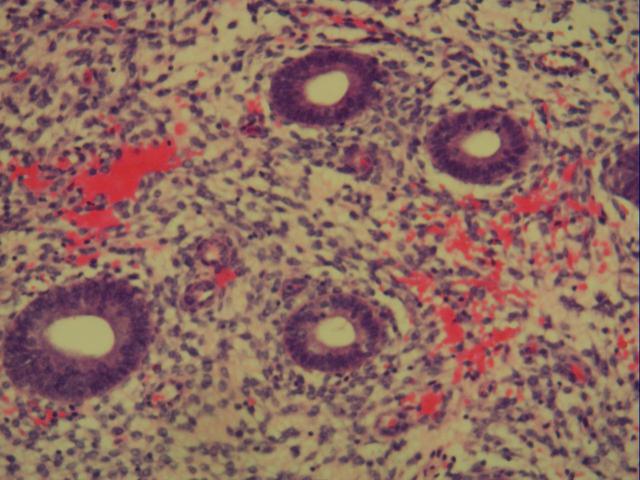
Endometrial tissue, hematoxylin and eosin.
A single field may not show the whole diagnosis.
Appearances are of proliferative-phase endometrium.